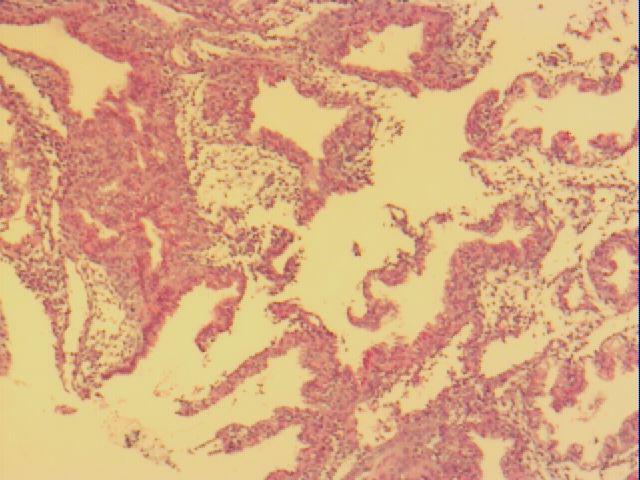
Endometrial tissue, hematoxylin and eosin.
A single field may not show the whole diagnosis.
The findings are those of secretory-phase endometrium.